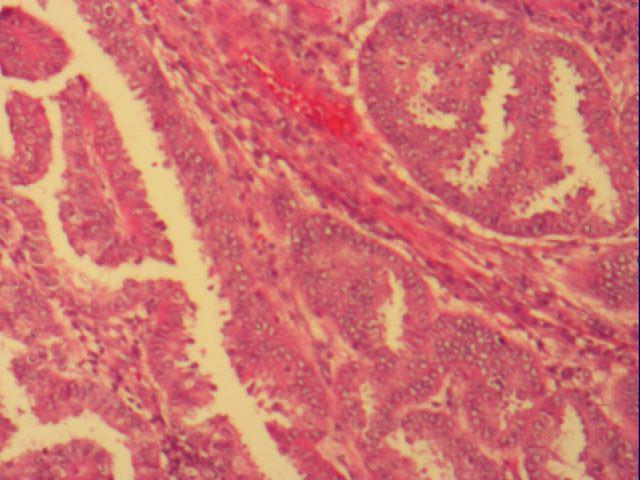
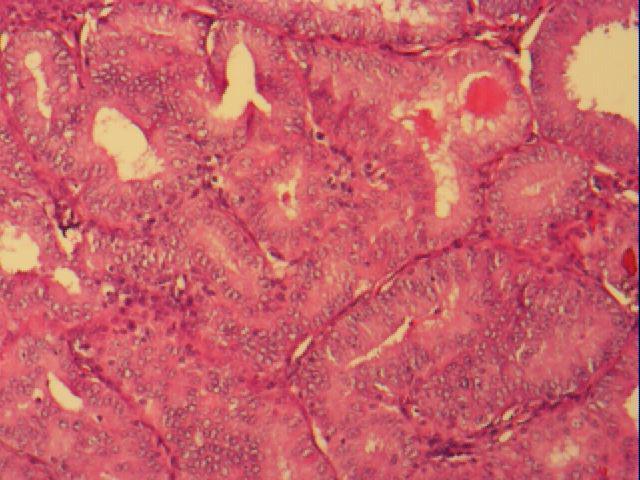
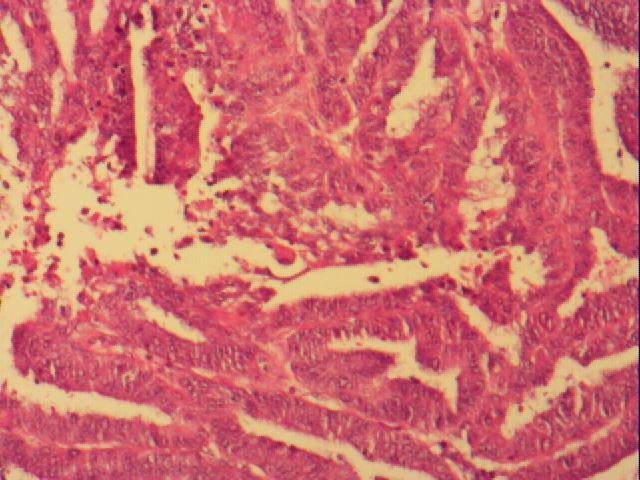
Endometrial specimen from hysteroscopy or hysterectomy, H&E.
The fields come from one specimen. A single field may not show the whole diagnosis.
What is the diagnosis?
Adenocarcinoma of the endometrium.